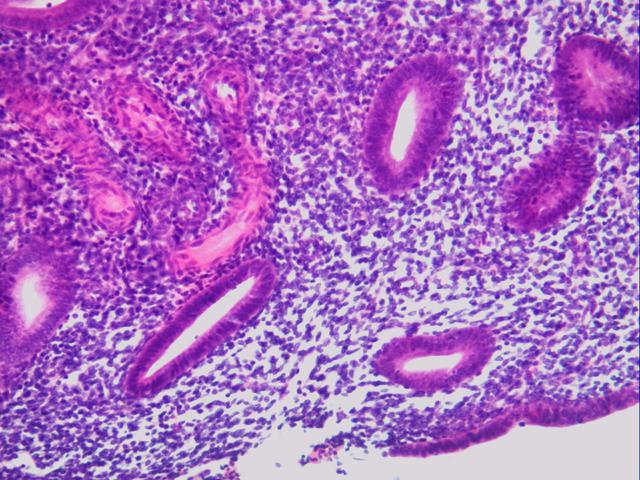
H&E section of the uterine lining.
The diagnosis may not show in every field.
Appearances are of a benign endometrial polyp.